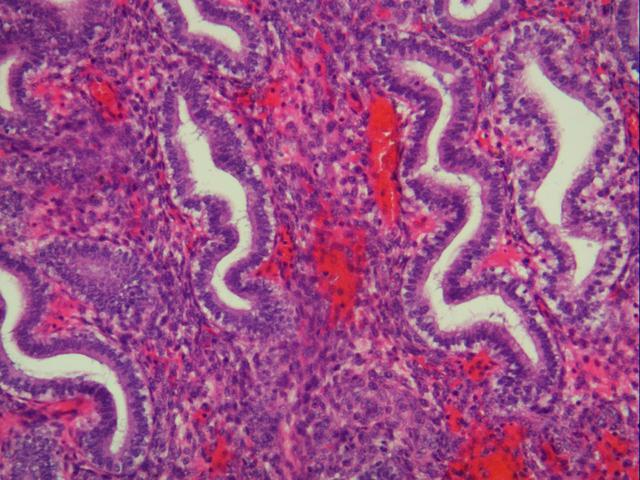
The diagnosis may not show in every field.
Endometrium, H&E.
The findings are those of secretory-phase endometrium.